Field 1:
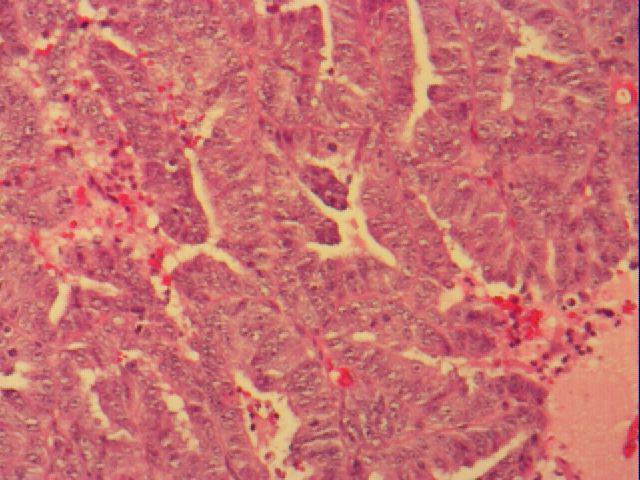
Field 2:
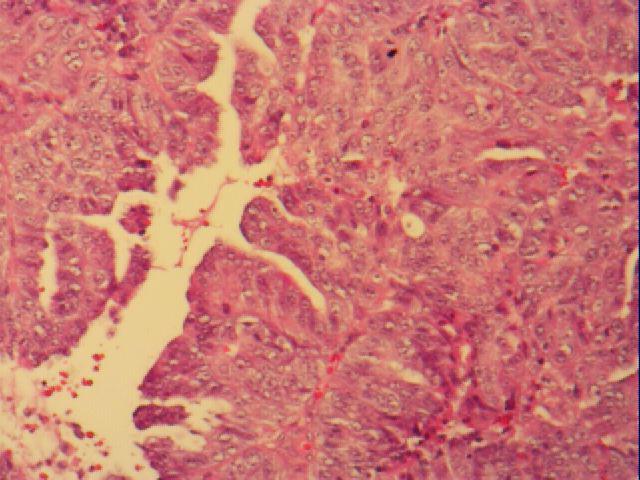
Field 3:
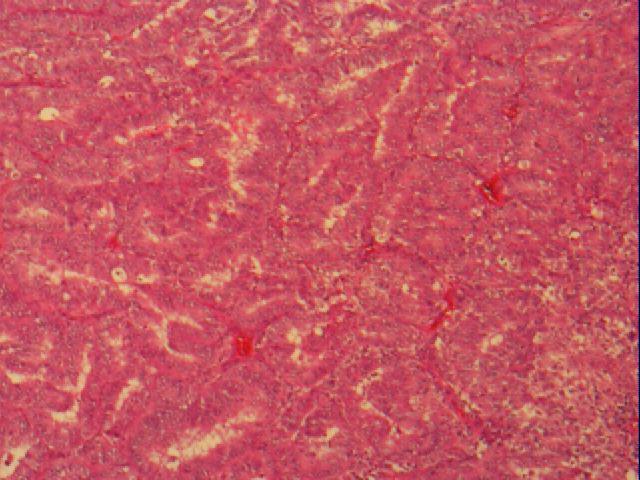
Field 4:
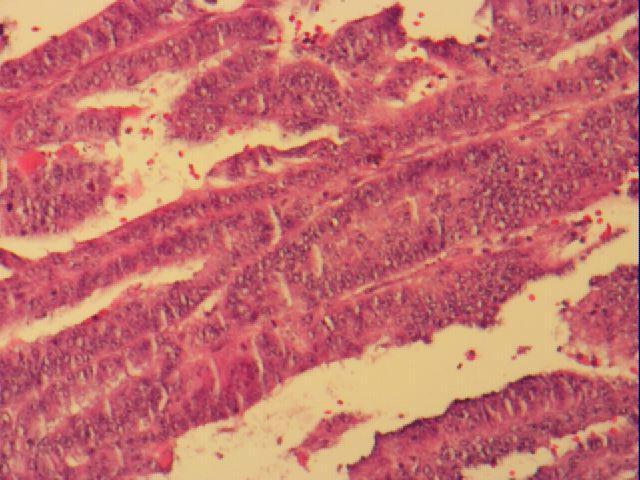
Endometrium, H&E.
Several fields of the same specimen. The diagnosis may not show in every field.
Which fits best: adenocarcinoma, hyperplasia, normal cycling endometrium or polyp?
Adenocarcinoma.